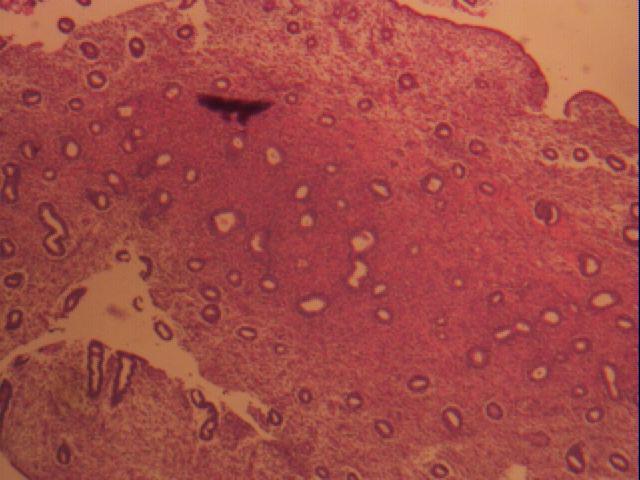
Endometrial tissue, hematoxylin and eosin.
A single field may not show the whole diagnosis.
Impression: benign endometrial polyp.